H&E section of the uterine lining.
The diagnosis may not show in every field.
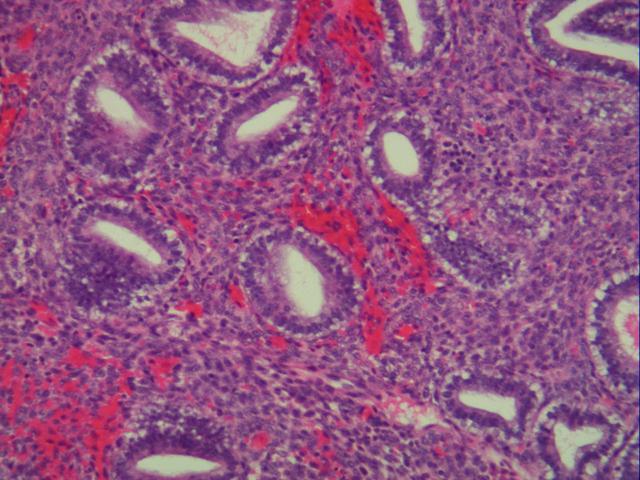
Appearances are of secretory-phase endometrium.